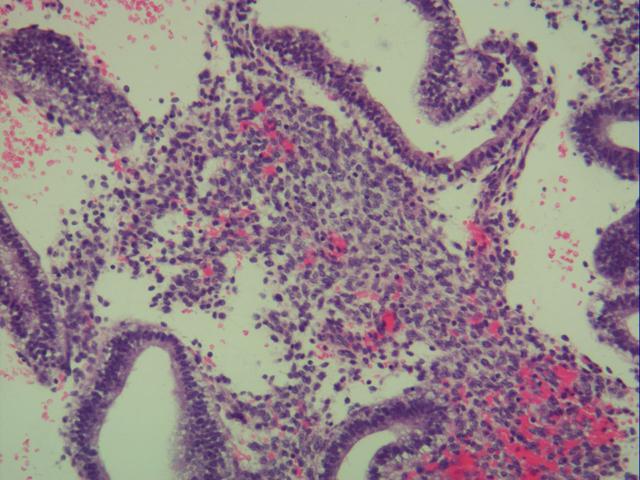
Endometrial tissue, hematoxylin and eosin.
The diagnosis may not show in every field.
Diagnosis: normal endometrium, secretory (luteal) phase.